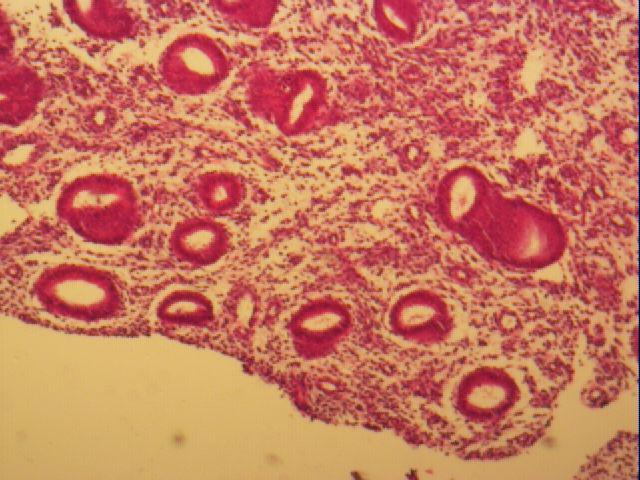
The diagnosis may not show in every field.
Endometrial tissue, hematoxylin and eosin.
Diagnosis: normal proliferative endometrium.